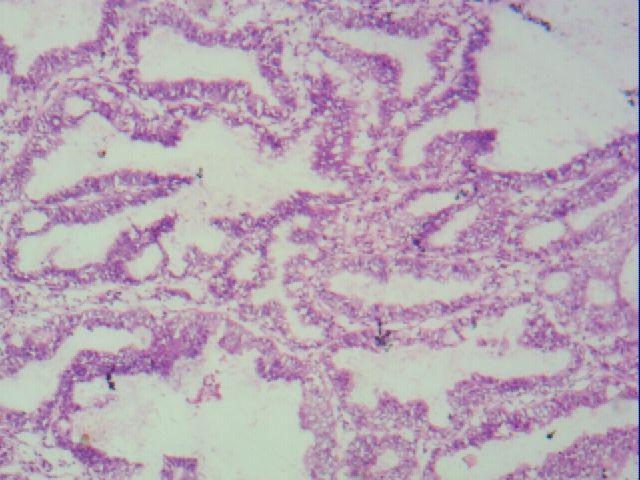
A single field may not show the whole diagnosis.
Endometrial specimen from hysteroscopy or hysterectomy, H&E.
Impression: complex endometrial hyperplasia.